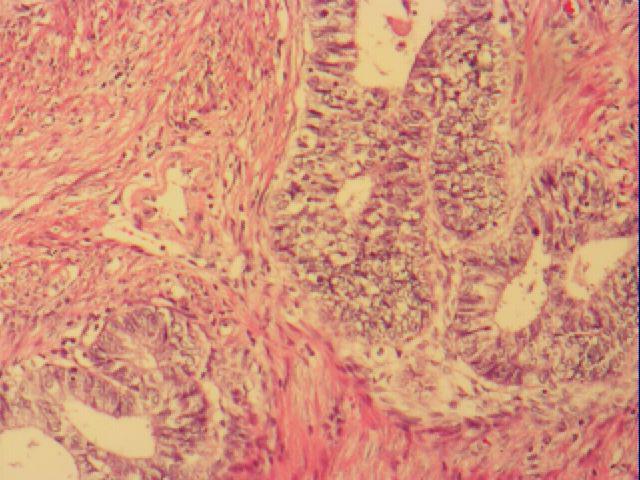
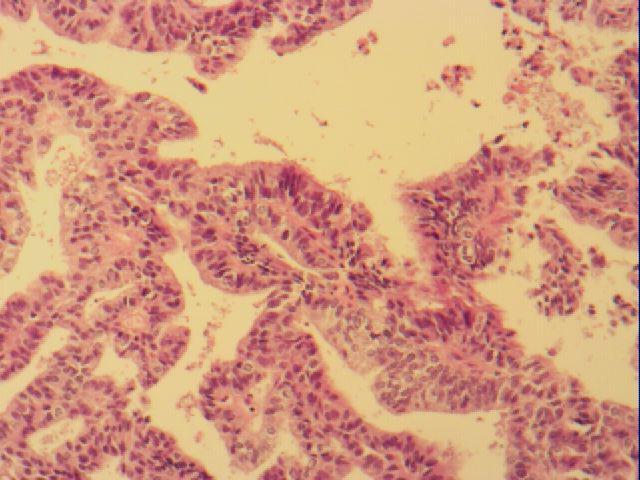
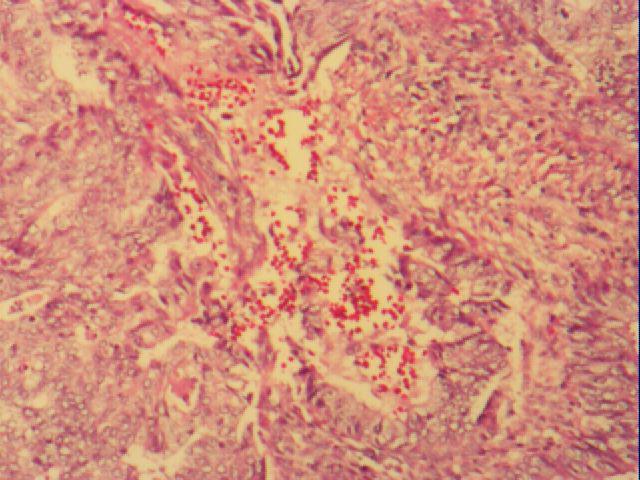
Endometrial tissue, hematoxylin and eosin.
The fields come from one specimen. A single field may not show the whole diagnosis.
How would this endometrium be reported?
Adenocarcinoma of the endometrium.